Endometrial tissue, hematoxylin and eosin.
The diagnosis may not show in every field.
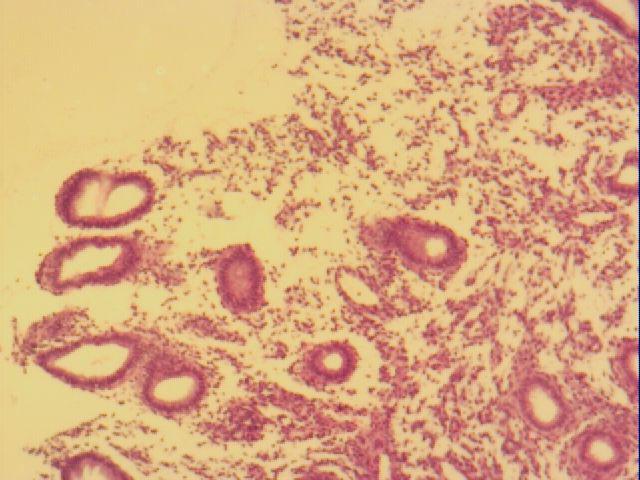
The findings are those of normal proliferative endometrium.